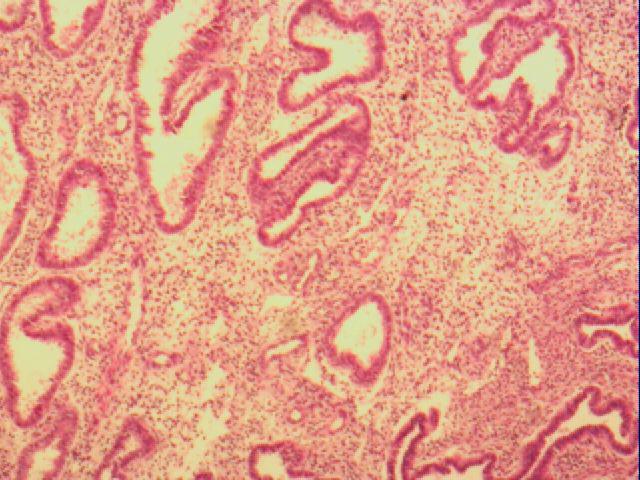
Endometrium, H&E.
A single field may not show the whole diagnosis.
Appearances are of secretory-phase endometrium.